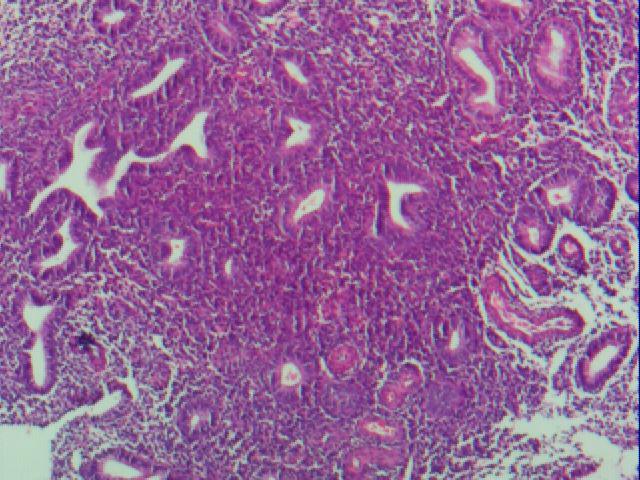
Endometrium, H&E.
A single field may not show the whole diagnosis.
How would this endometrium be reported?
Endometrial polyp.